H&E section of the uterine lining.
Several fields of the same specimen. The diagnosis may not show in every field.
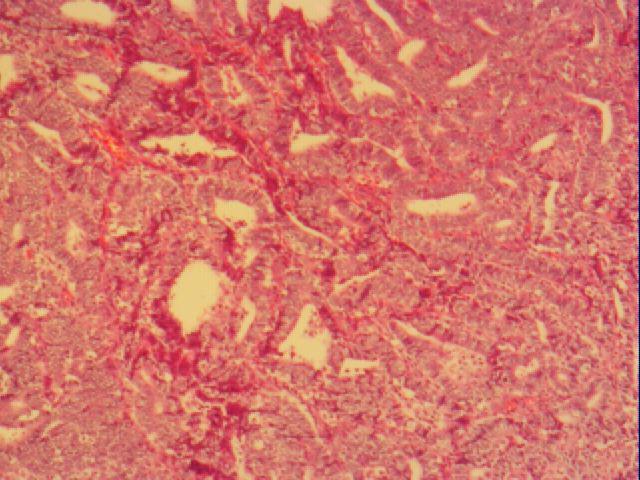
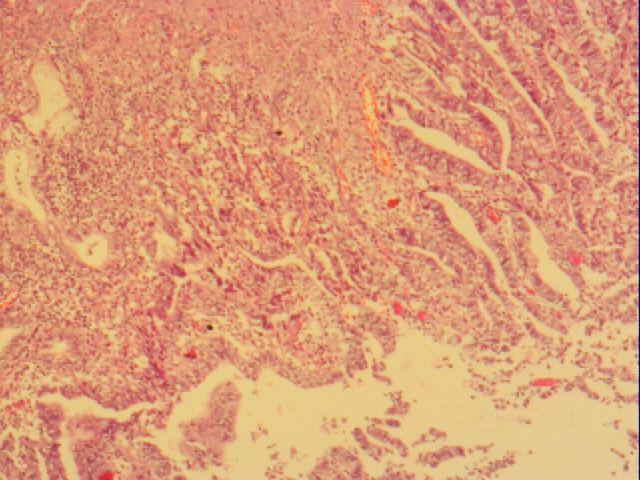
The findings are those of endometrial adenocarcinoma.